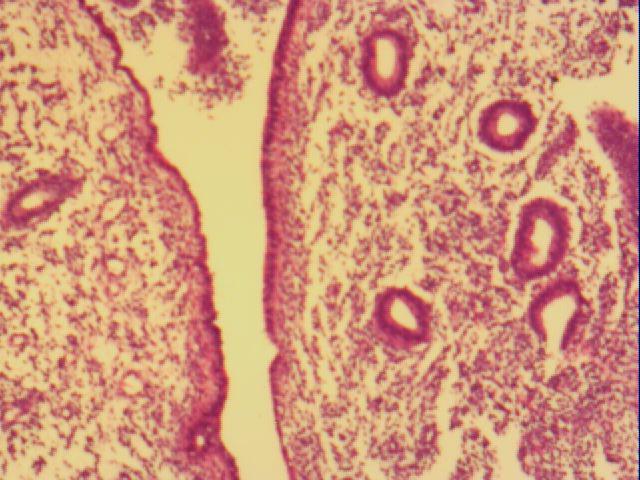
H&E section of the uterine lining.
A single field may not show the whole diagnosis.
Diagnosis: benign endometrial polyp.